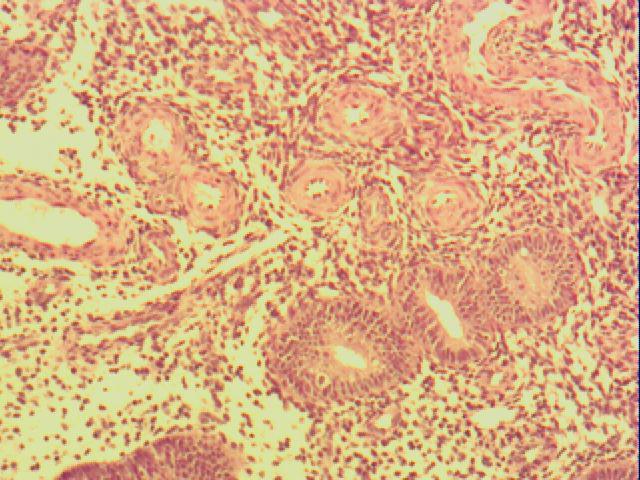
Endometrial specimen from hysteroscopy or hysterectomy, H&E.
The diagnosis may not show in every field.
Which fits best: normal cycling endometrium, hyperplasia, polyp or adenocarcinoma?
Polyp.